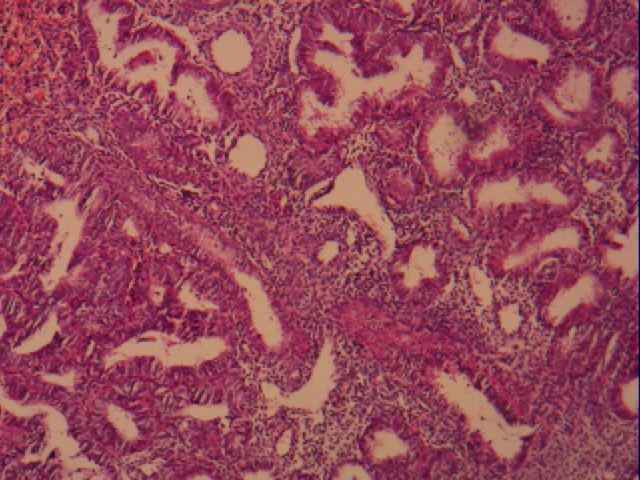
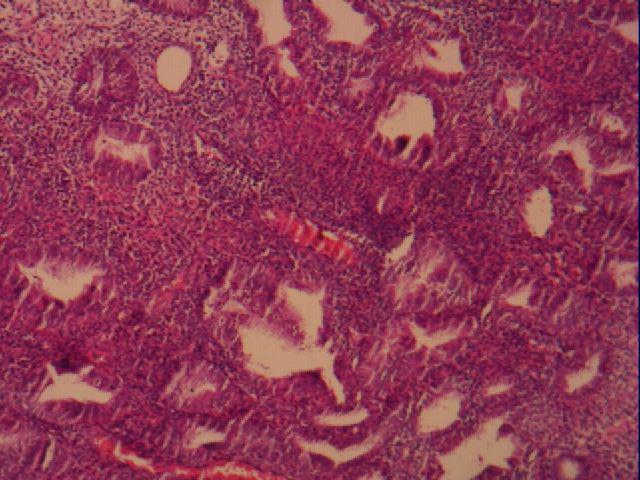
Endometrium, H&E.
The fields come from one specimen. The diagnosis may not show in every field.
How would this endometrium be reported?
Endometrial hyperplasia, complex pattern.